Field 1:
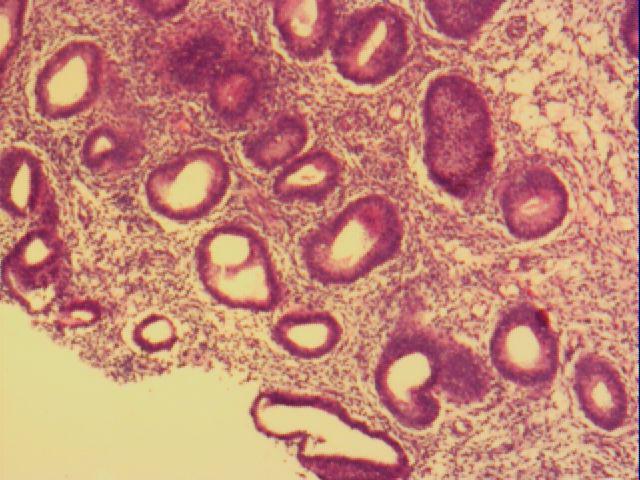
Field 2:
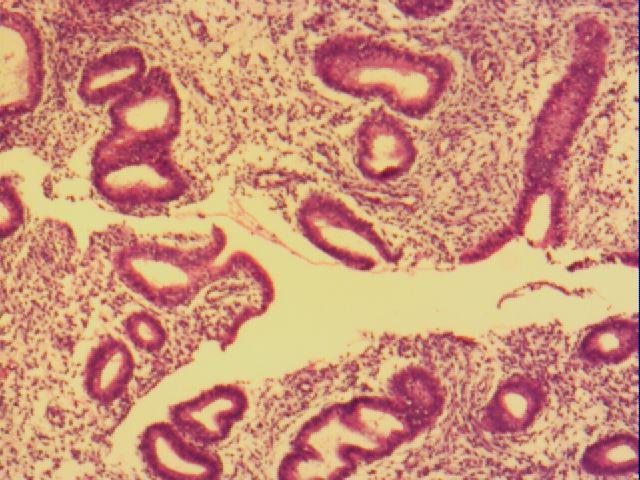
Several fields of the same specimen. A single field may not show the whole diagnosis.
Endometrial specimen from hysteroscopy or hysterectomy, H&E.
Impression: benign endometrial polyp.